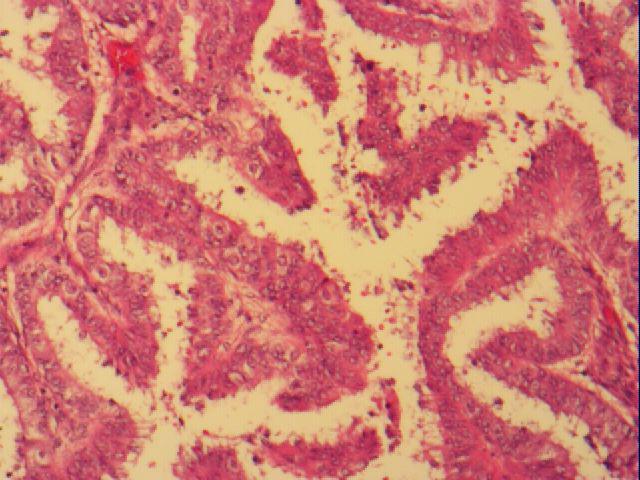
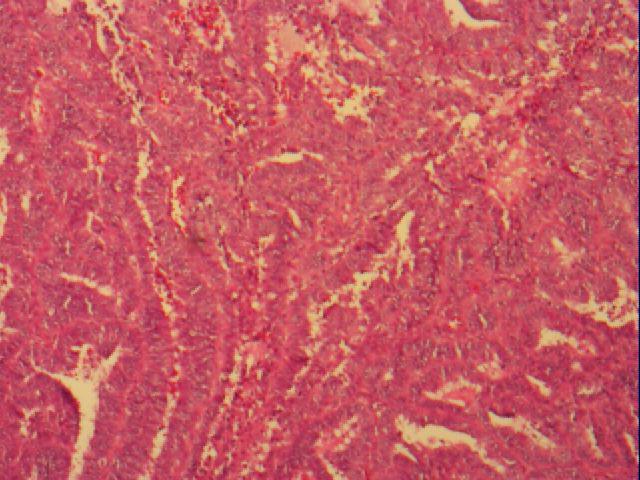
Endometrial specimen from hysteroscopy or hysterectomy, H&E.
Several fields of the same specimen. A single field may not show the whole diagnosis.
The findings are those of endometrial adenocarcinoma.